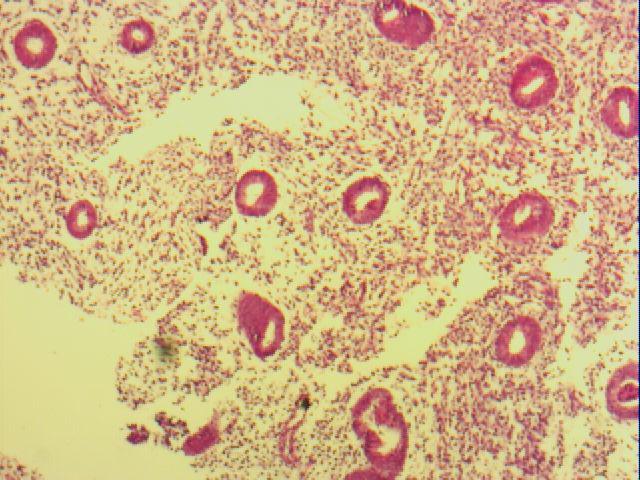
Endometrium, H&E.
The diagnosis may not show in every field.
Appearances are of proliferative-phase endometrium.